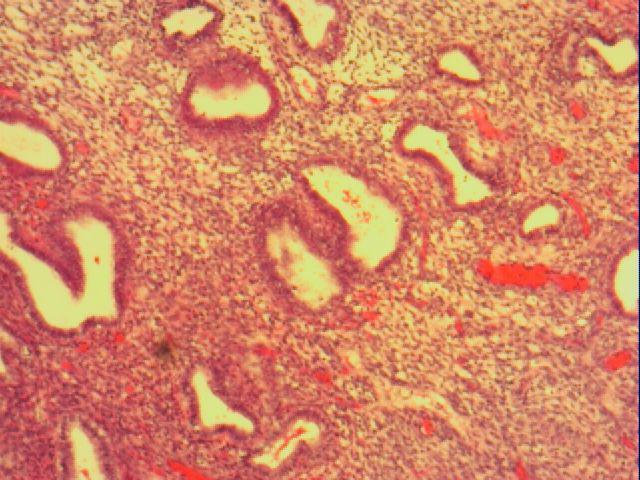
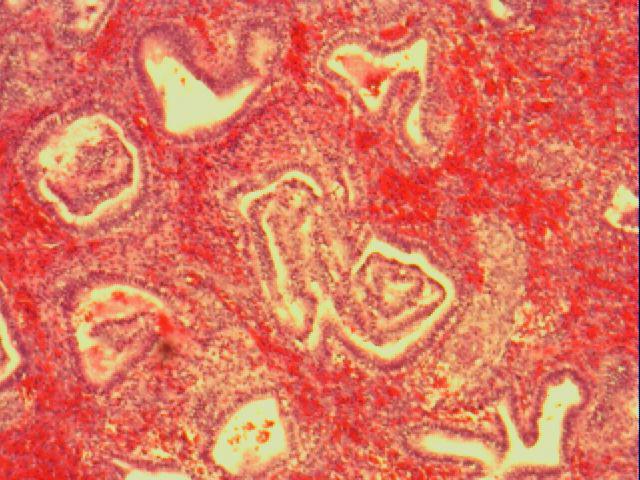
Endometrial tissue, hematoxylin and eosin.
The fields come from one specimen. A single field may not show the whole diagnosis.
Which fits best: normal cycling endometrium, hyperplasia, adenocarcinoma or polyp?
Normal cycling endometrium.
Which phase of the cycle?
Secretory.